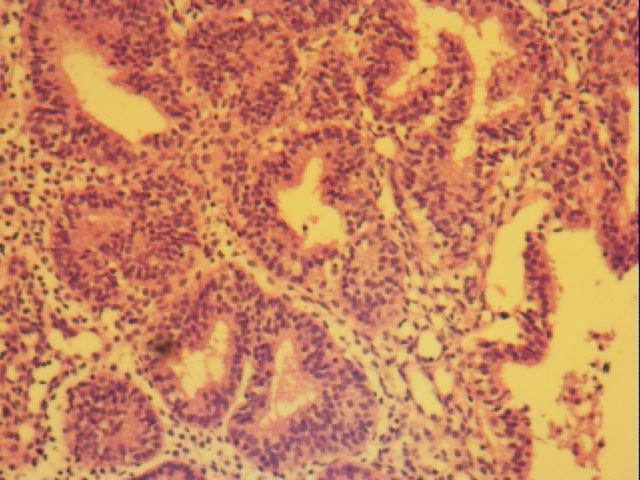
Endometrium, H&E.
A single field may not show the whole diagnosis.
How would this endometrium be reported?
Complex endometrial hyperplasia.